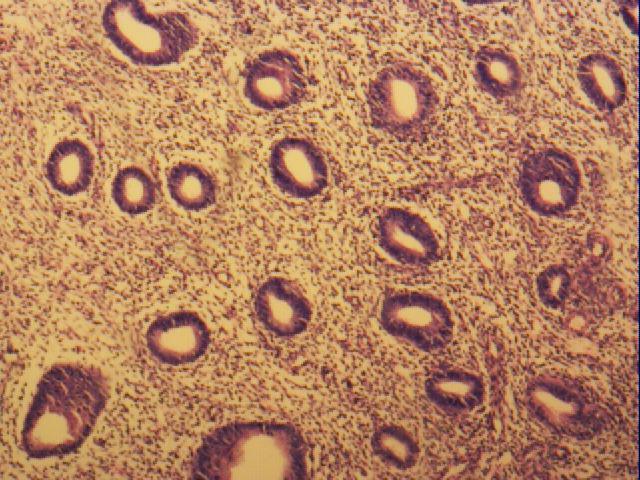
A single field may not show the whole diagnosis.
H&E section of the uterine lining.
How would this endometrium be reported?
Proliferative-phase endometrium.